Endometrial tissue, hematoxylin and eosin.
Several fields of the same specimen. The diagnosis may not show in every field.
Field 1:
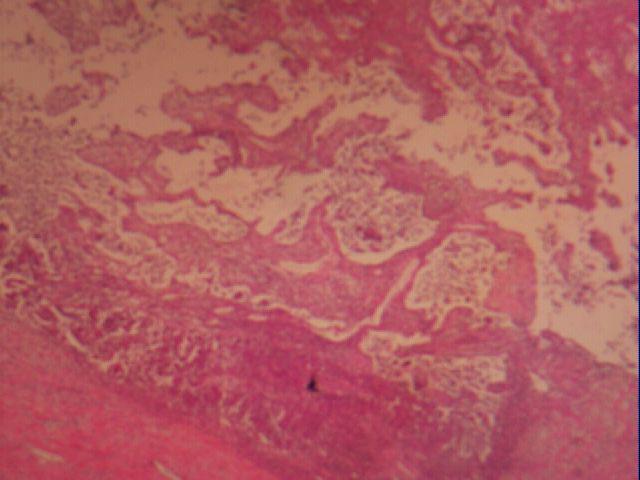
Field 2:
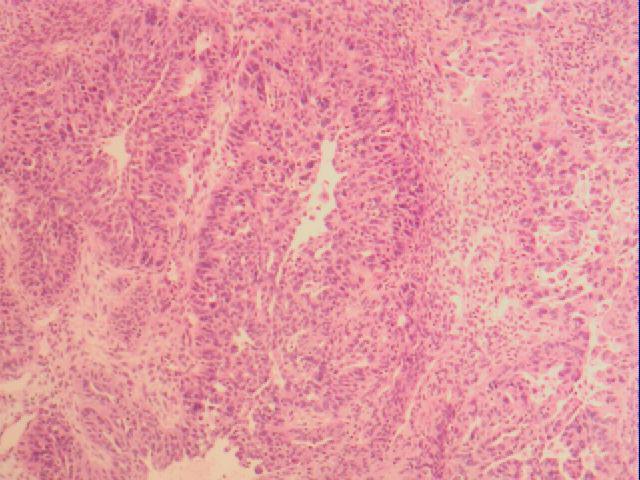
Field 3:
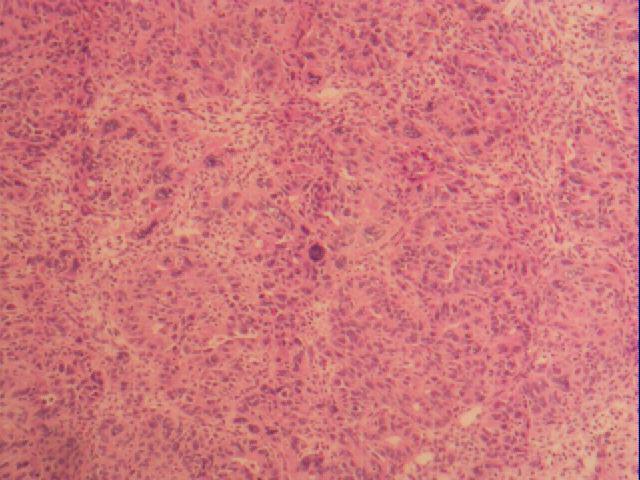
Impression: adenocarcinoma of the endometrium.